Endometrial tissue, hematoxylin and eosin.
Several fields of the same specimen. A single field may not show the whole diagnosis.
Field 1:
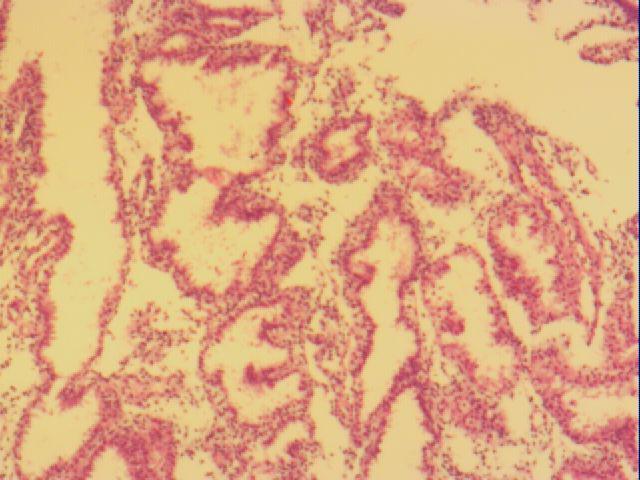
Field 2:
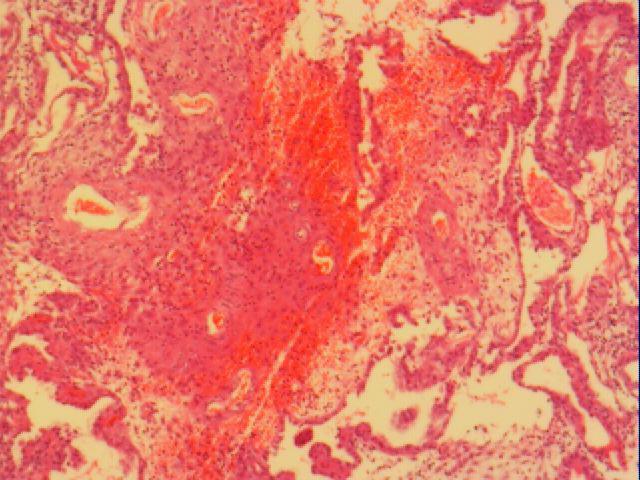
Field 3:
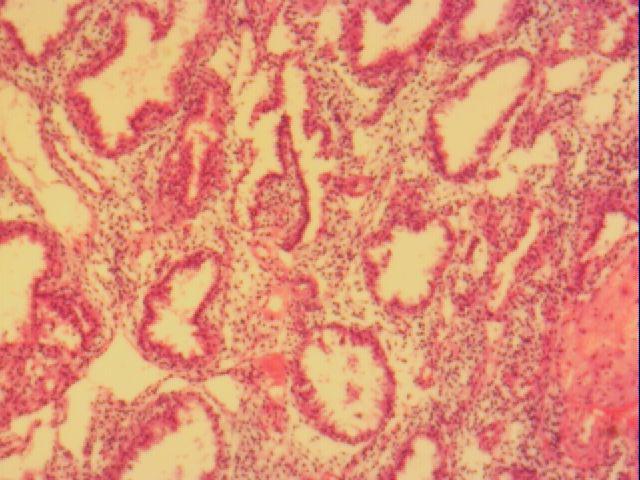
Appearances are of normal secretory endometrium.